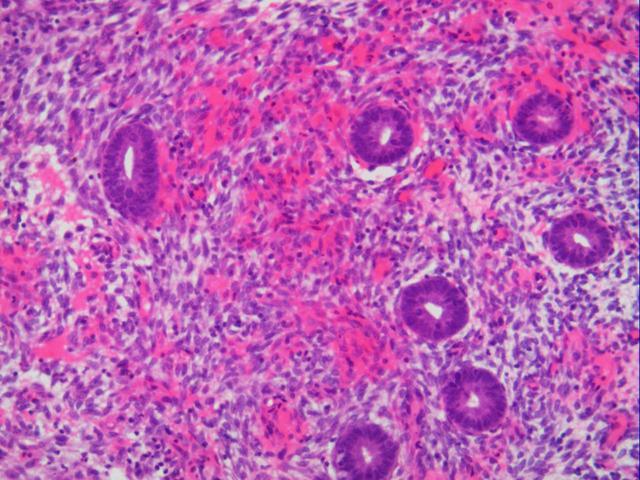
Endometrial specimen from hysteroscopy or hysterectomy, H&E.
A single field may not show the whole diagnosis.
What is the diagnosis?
Endometrial polyp.